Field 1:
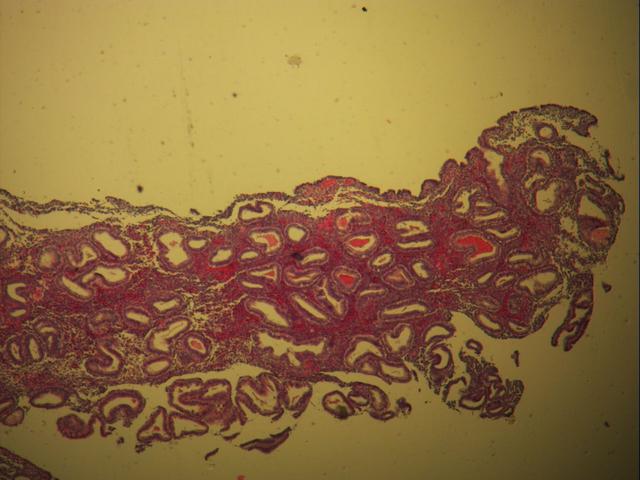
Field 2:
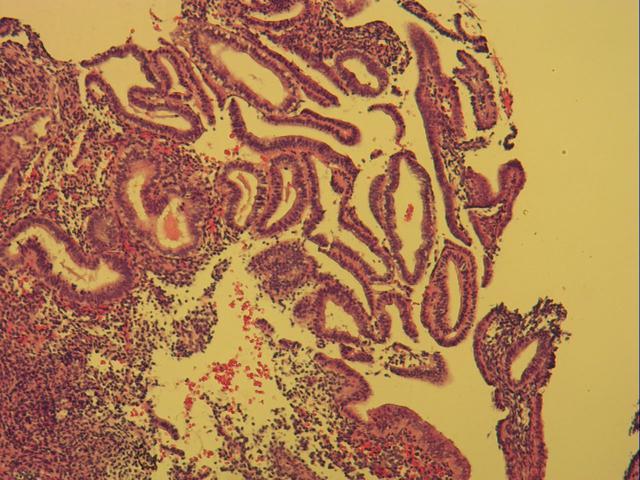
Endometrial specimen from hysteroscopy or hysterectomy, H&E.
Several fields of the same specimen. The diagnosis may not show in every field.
The tissue shows normal secretory endometrium.